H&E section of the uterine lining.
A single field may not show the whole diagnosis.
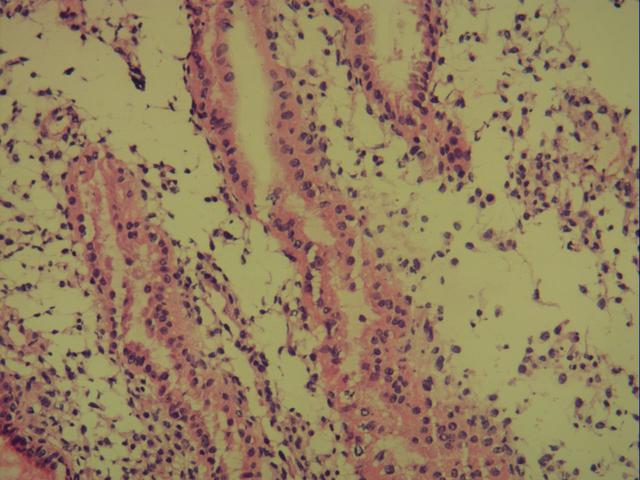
Diagnosis: normal endometrium, secretory (luteal) phase.